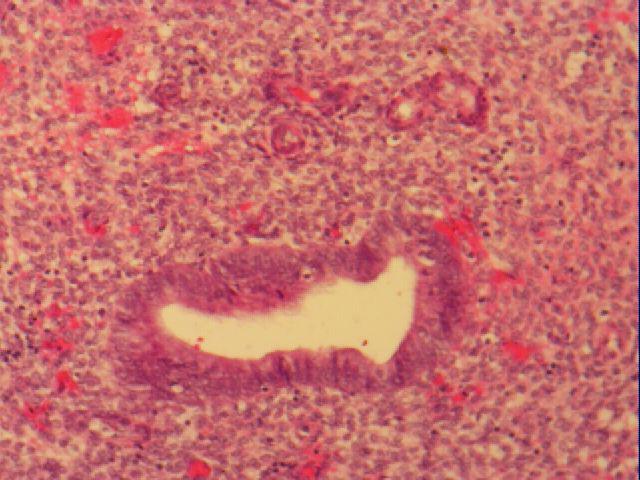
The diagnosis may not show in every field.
H&E section of the uterine lining.
Diagnosis: benign endometrial polyp.